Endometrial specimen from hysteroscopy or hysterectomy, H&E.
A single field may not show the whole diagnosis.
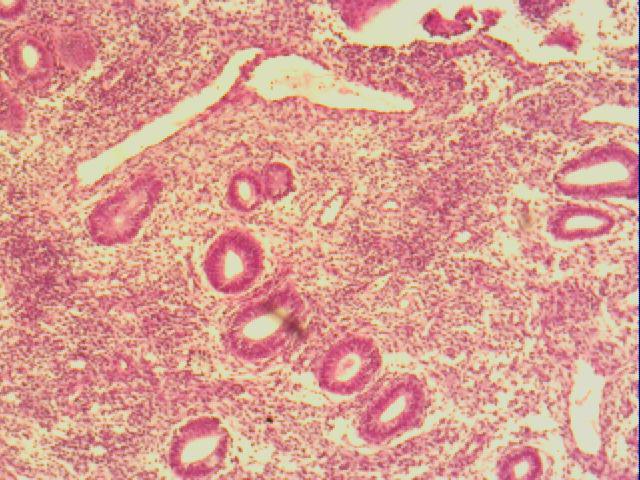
Impression: normal proliferative endometrium.